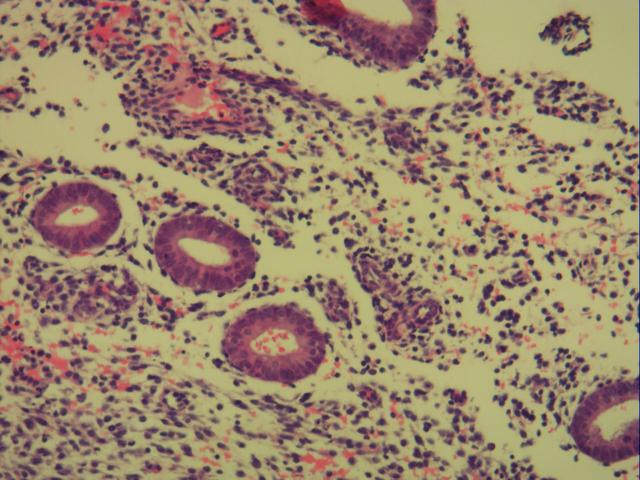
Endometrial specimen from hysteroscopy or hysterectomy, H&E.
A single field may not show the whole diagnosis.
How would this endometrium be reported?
Normal proliferative endometrium.